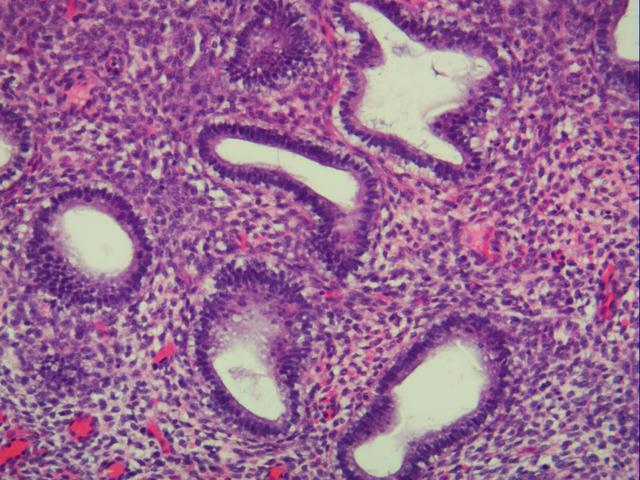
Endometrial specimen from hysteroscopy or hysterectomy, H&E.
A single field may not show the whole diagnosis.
The tissue shows normal endometrium, secretory (luteal) phase.